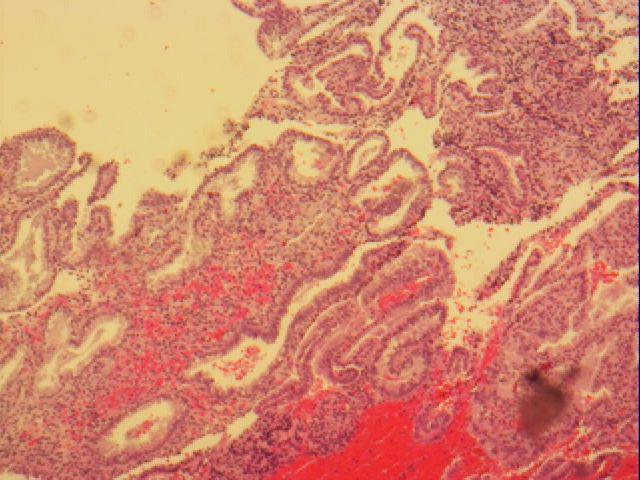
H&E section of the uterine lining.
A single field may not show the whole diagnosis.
Diagnosis: normal endometrium, secretory (luteal) phase.